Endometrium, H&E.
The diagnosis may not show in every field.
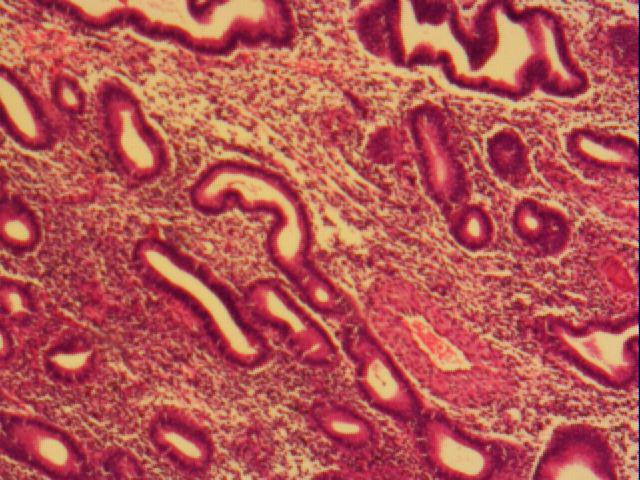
Appearances are of an endometrial polyp.